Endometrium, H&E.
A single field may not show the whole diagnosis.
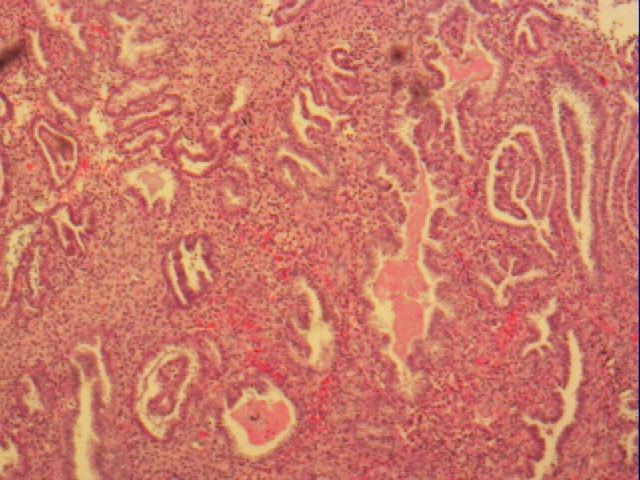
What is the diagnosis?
Normal endometrium, secretory (luteal) phase.